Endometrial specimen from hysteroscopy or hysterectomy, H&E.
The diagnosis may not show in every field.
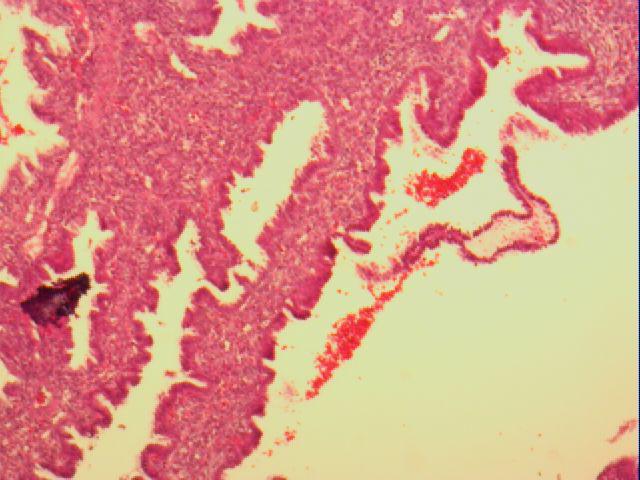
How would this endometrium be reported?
Normal endometrium, secretory (luteal) phase.